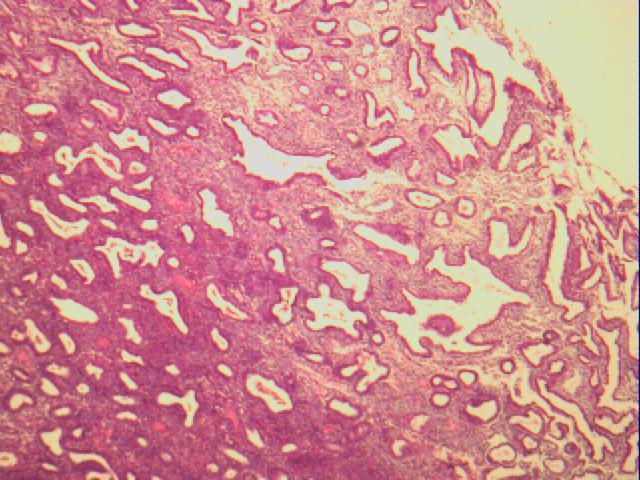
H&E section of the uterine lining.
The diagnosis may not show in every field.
Impression: complex endometrial hyperplasia.